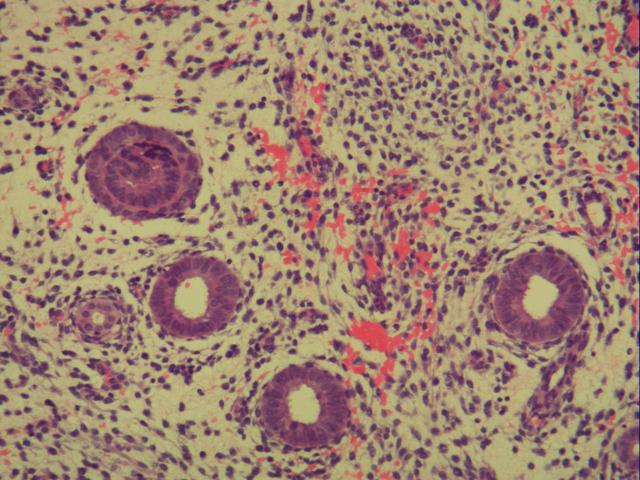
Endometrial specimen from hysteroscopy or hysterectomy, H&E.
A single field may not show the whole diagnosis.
The tissue shows normal endometrium, proliferative (follicular) phase.